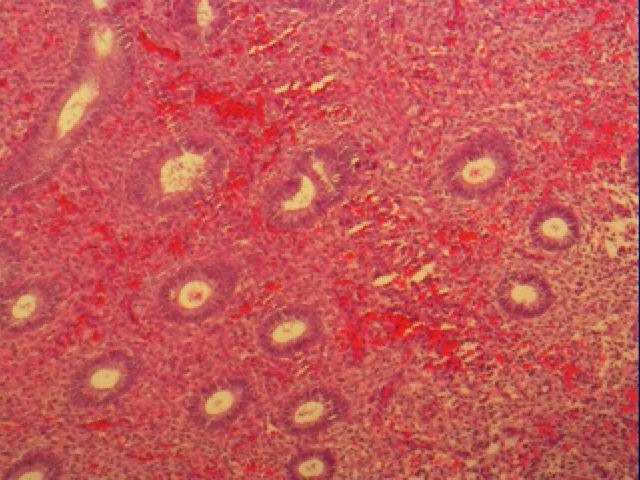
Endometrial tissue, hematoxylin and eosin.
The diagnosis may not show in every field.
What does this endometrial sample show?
Proliferative-phase endometrium.